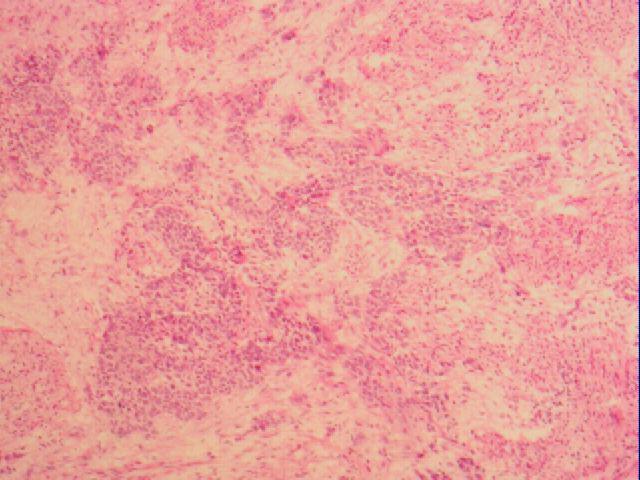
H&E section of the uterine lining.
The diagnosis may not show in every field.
Impression: adenocarcinoma of the endometrium.